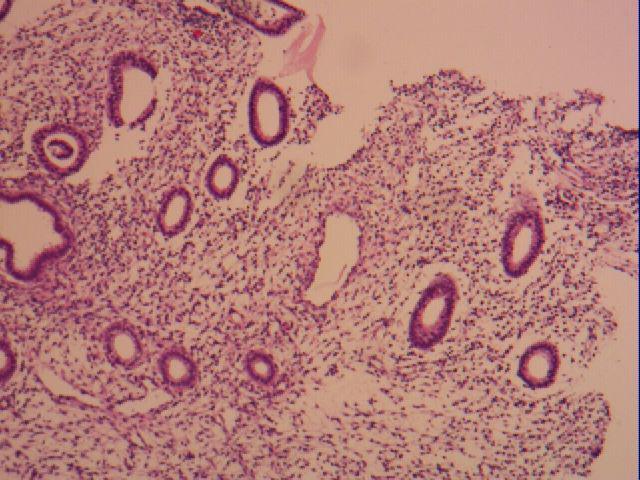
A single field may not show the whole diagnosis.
H&E section of the uterine lining.
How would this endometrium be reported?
Normal endometrium, proliferative (follicular) phase.